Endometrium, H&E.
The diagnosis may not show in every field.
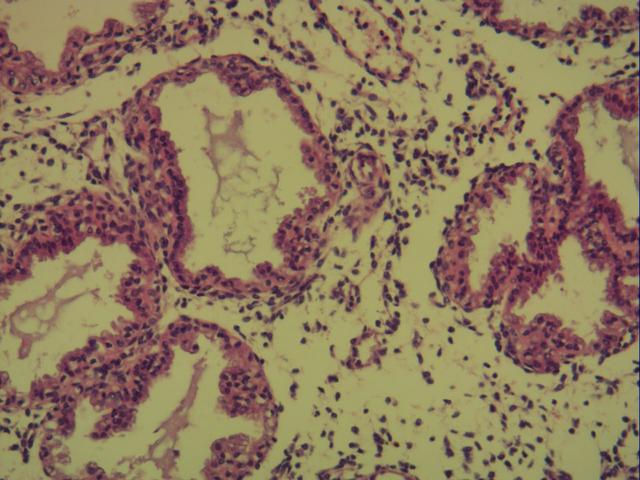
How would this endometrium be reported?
Normal endometrium, secretory (luteal) phase.